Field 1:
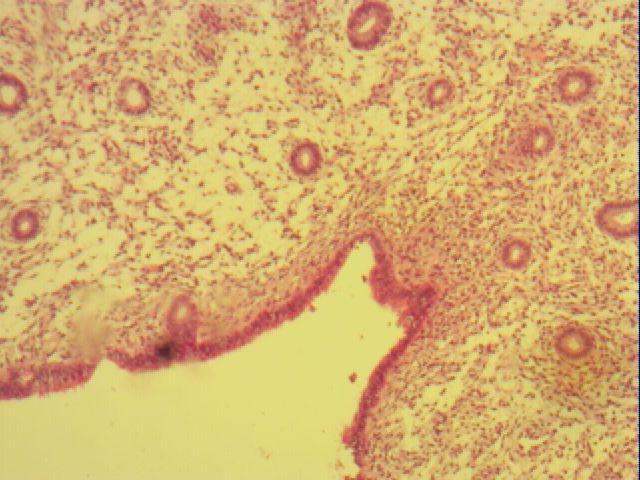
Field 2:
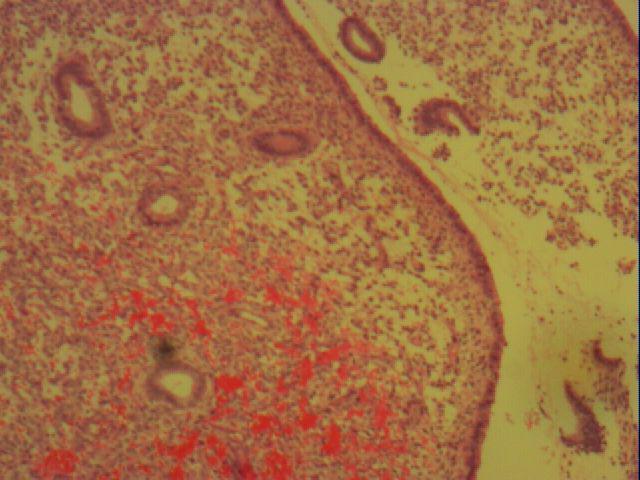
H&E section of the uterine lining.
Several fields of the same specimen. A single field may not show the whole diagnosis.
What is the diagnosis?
Endometrial polyp.